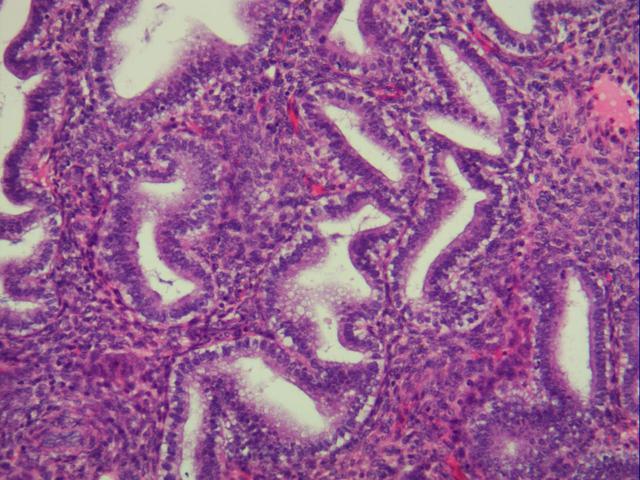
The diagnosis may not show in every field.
Endometrium, H&E.
Diagnosis: normal secretory endometrium.